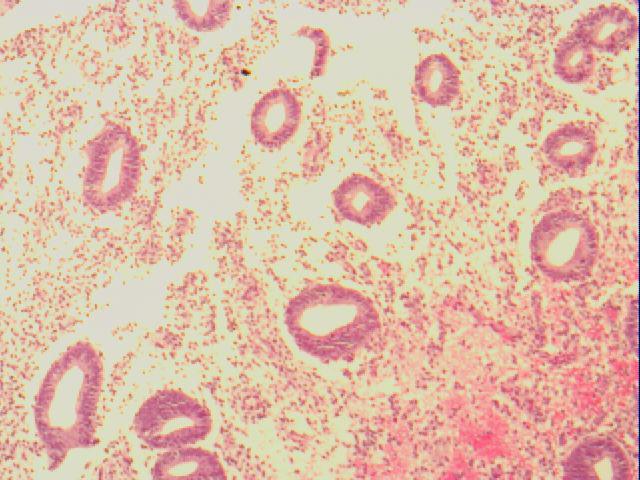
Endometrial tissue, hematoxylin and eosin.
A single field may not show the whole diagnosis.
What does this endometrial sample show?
Normal endometrium, proliferative (follicular) phase.